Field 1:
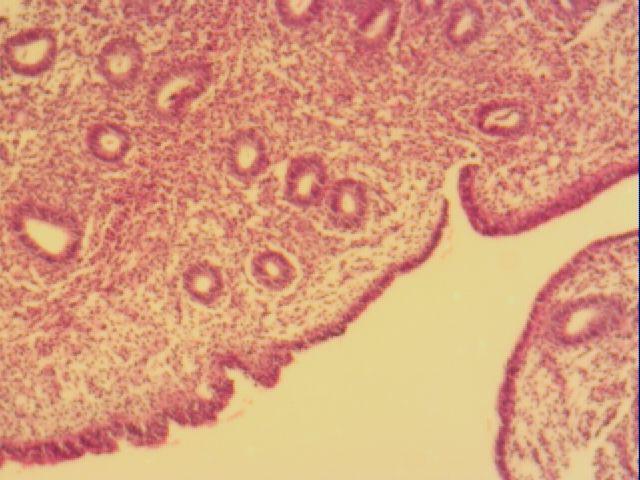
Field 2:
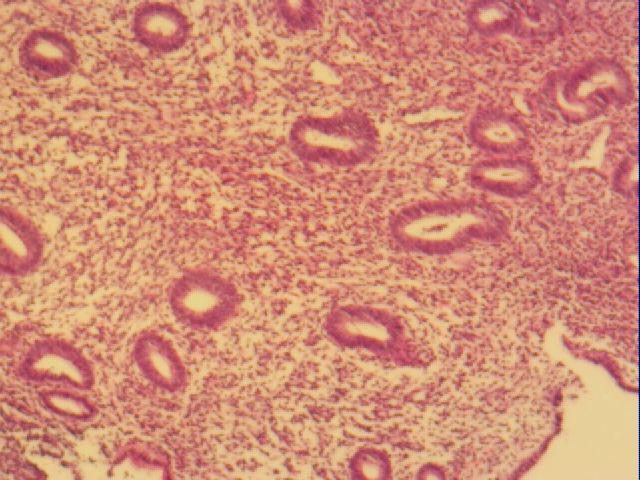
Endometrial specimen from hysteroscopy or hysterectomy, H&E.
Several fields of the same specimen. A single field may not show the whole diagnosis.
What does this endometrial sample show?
Normal proliferative endometrium.